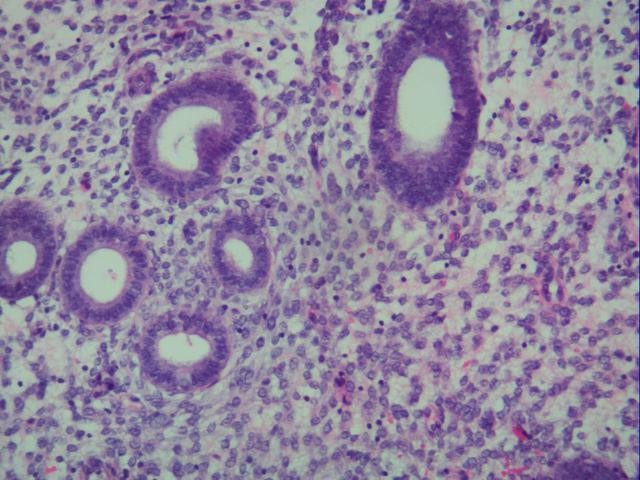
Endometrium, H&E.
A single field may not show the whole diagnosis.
The tissue shows normal proliferative endometrium.